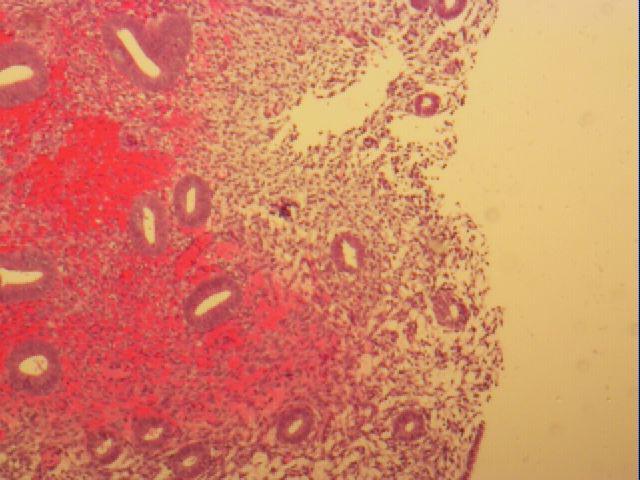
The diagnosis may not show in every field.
Endometrial specimen from hysteroscopy or hysterectomy, H&E.
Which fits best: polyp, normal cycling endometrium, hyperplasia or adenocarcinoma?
Normal cycling endometrium.
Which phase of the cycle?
Proliferative.